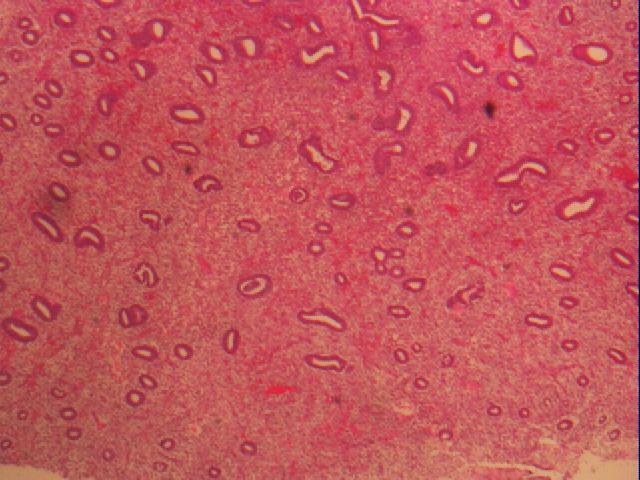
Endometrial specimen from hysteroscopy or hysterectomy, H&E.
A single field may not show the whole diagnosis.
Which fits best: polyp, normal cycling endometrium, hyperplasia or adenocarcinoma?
Normal cycling endometrium.
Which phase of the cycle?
Proliferative.